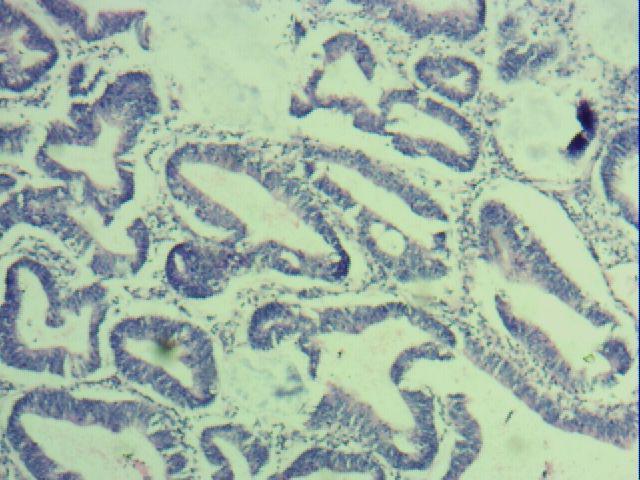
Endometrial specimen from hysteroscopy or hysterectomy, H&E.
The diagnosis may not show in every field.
Impression: endometrial hyperplasia, complex pattern.